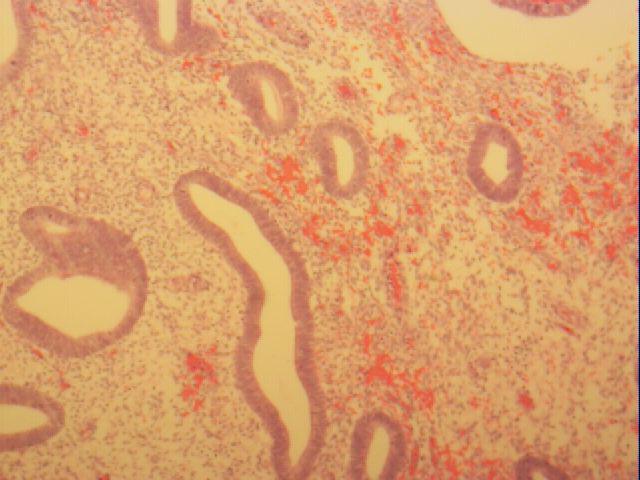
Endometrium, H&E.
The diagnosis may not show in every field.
Impression: proliferative-phase endometrium.